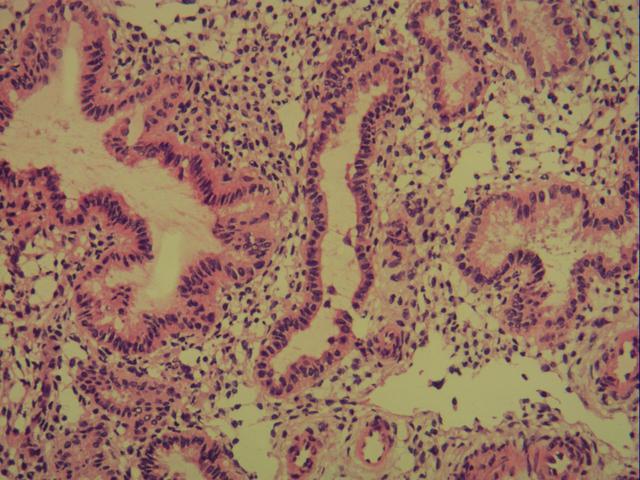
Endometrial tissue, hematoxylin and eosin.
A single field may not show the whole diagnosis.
Impression: normal secretory endometrium.